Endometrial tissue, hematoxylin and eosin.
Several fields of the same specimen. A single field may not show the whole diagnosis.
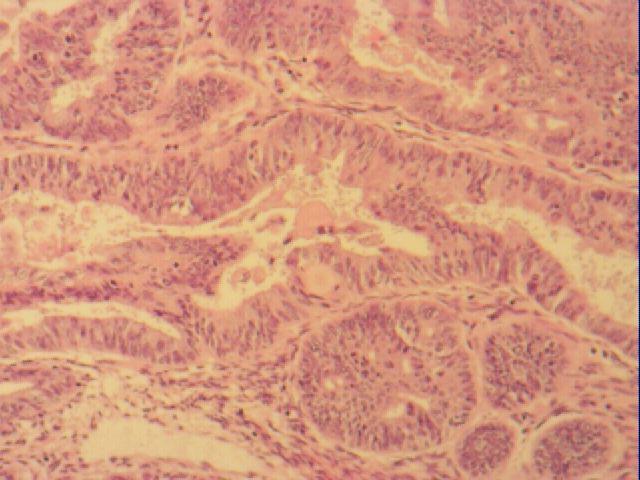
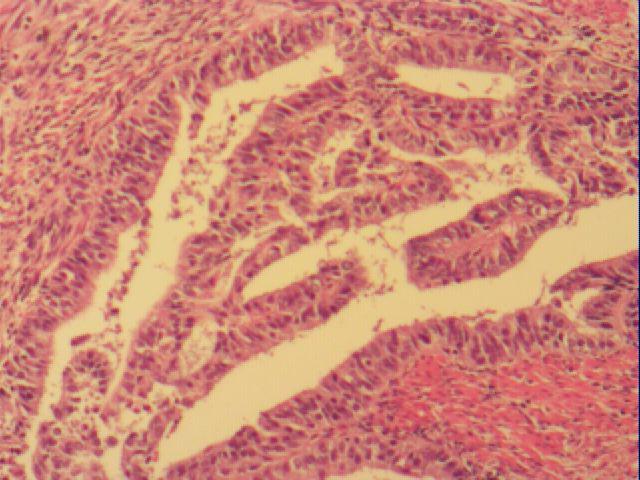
Diagnosis: adenocarcinoma of the endometrium.